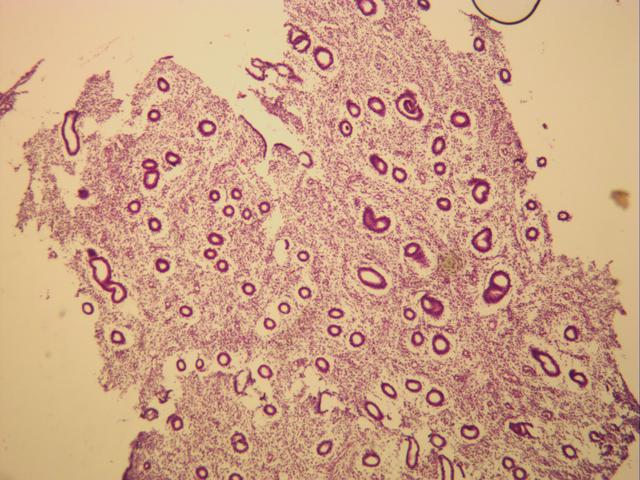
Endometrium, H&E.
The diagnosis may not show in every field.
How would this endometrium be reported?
Normal proliferative endometrium.